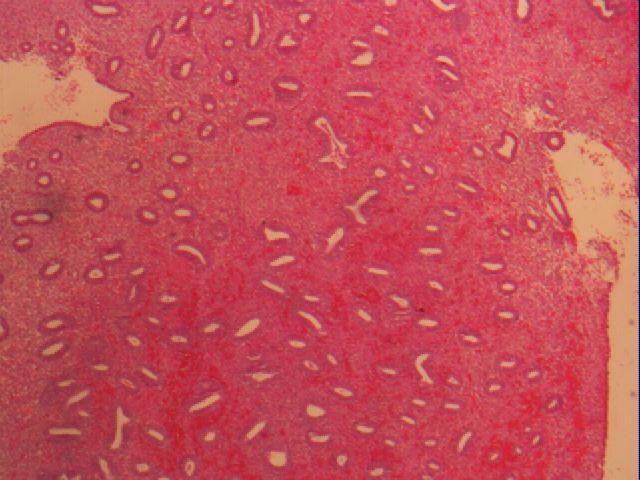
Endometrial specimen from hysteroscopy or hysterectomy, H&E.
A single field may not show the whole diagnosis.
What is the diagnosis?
Normal endometrium, proliferative (follicular) phase.